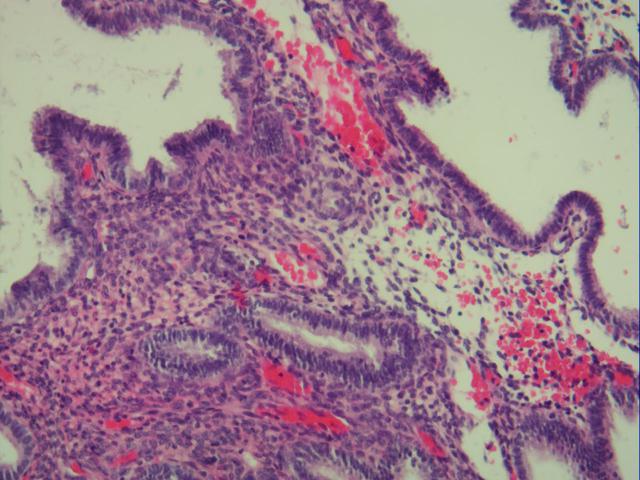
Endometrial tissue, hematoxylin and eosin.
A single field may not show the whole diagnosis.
Impression: normal endometrium, secretory (luteal) phase.